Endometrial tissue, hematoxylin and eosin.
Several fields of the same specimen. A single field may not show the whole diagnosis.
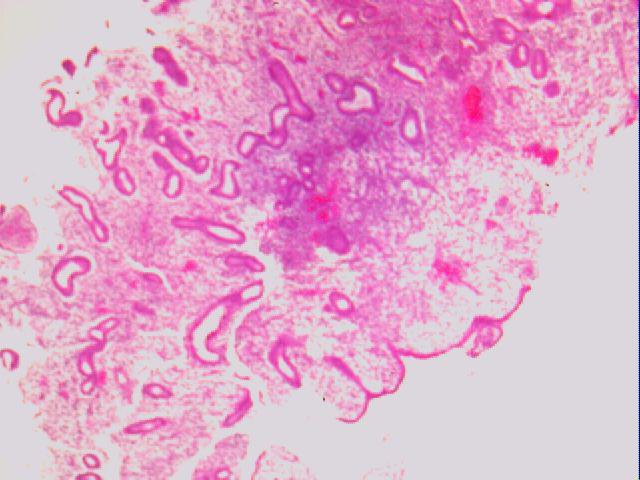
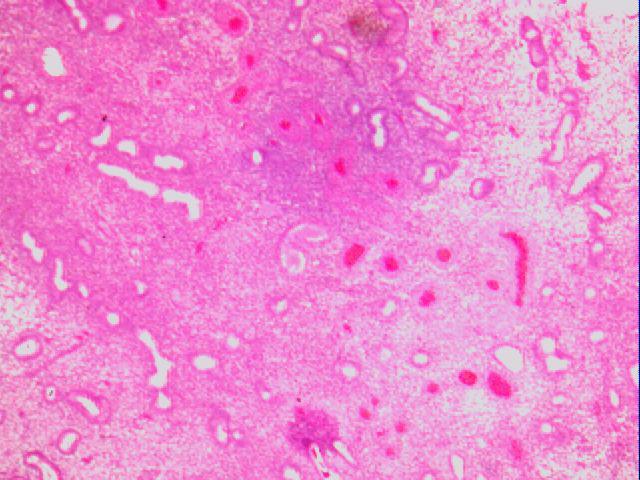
Impression: endometrial polyp.